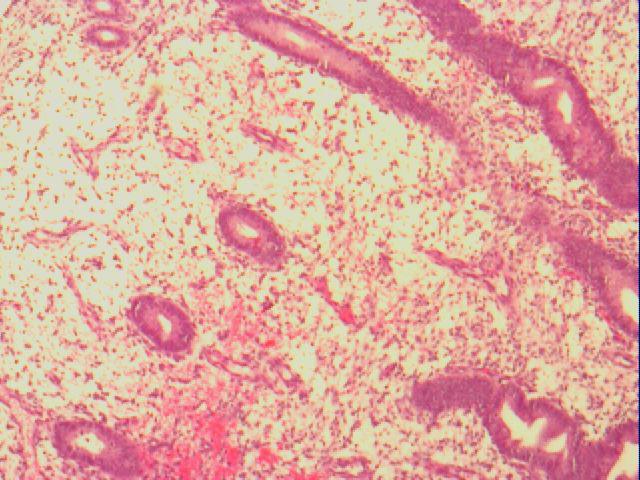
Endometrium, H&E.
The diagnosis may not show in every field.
Diagnosis: proliferative-phase endometrium.